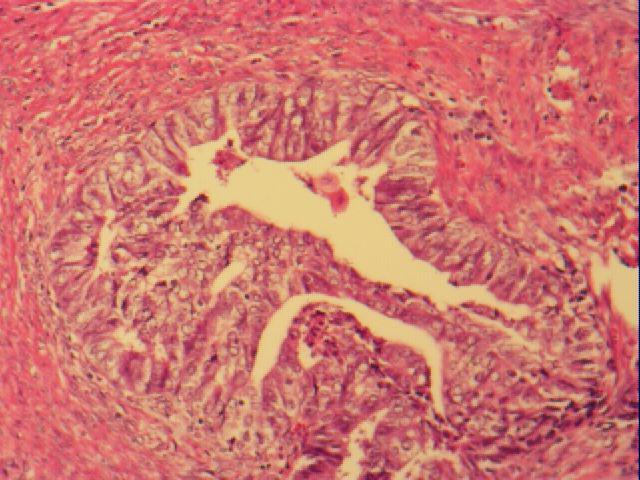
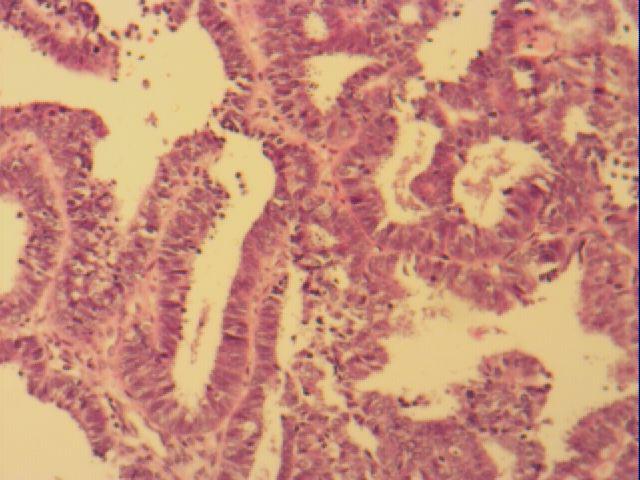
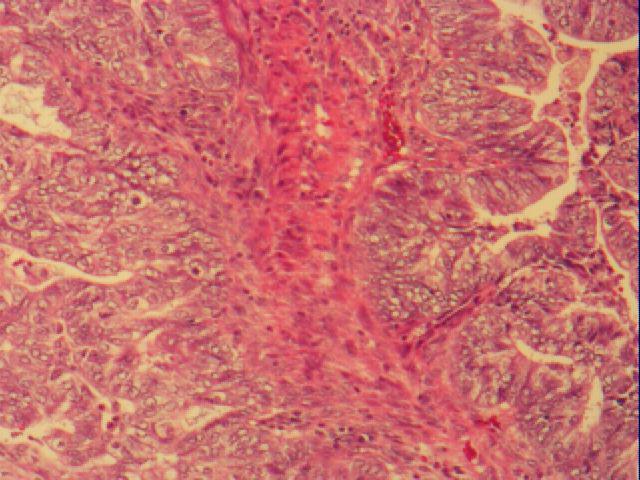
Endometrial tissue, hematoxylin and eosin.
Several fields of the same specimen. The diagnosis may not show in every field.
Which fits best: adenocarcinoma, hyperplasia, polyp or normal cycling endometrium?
Adenocarcinoma.